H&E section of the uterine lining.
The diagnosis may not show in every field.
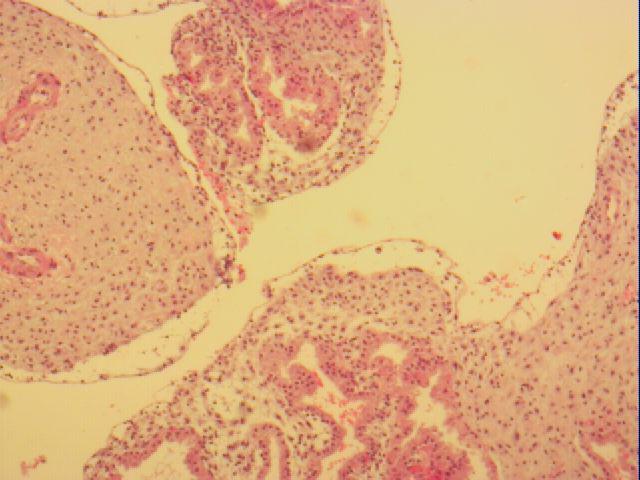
The tissue shows secretory-phase endometrium.